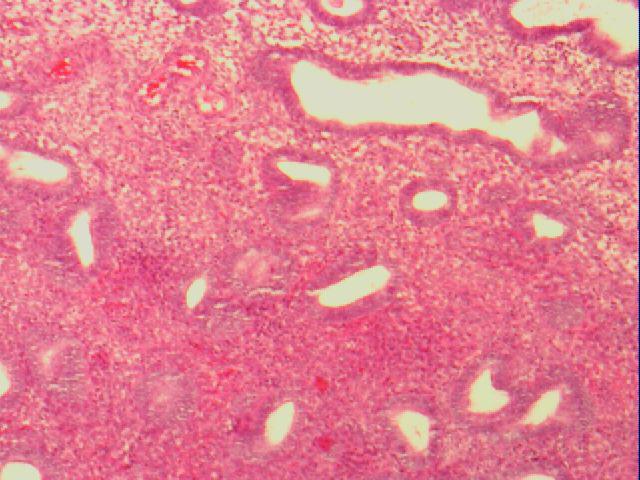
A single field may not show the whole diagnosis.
Endometrial tissue, hematoxylin and eosin.
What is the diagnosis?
Endometrial polyp.